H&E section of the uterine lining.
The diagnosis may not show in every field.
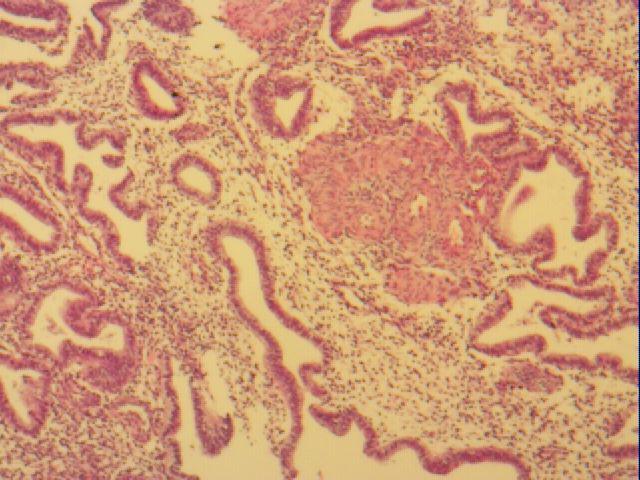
The tissue shows normal secretory endometrium.